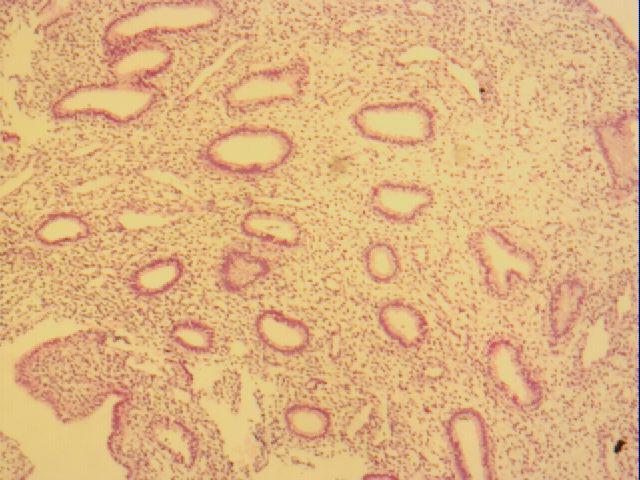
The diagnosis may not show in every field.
Endometrial specimen from hysteroscopy or hysterectomy, H&E.
Appearances are of proliferative-phase endometrium.